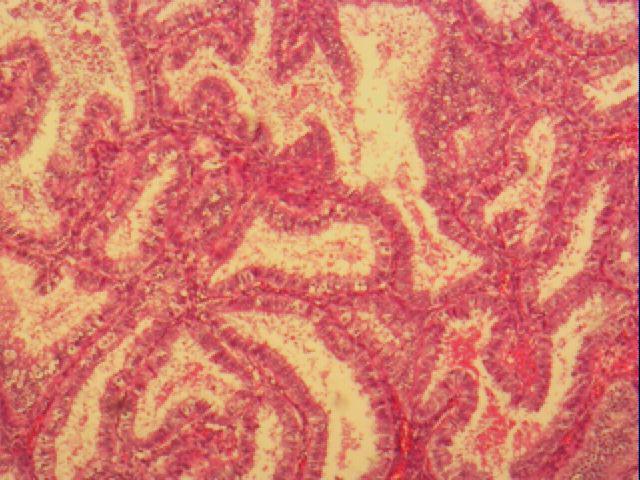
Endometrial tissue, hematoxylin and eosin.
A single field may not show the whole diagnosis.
Diagnosis: normal endometrium, secretory (luteal) phase.